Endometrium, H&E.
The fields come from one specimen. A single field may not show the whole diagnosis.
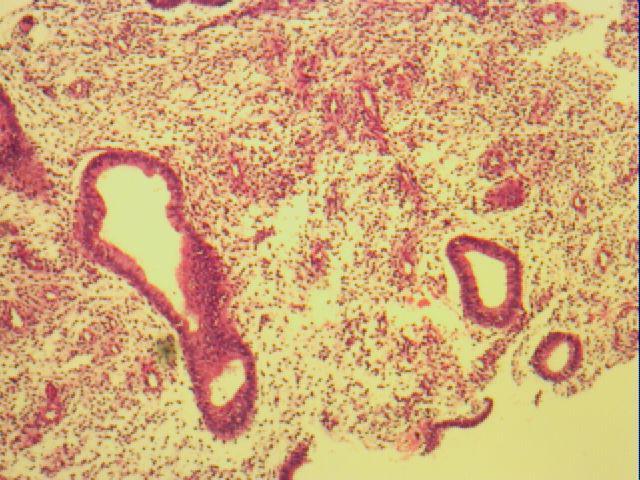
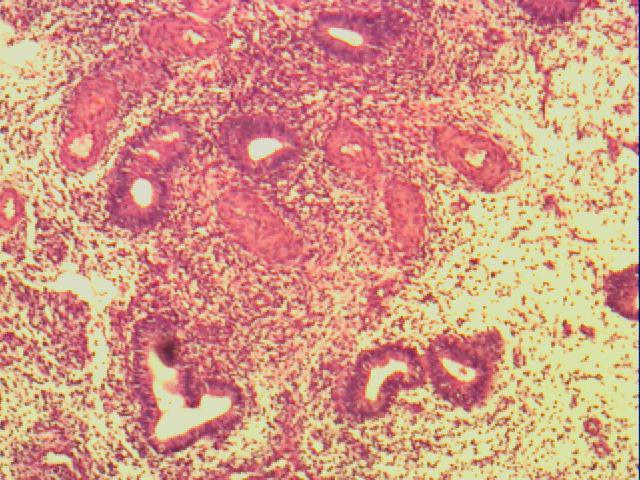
Diagnosis: benign endometrial polyp.